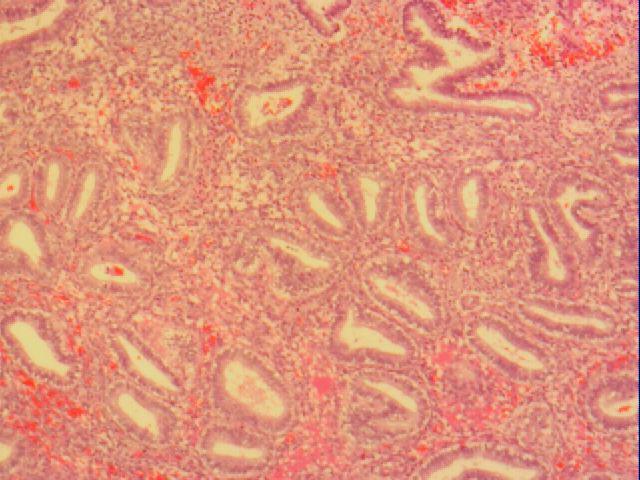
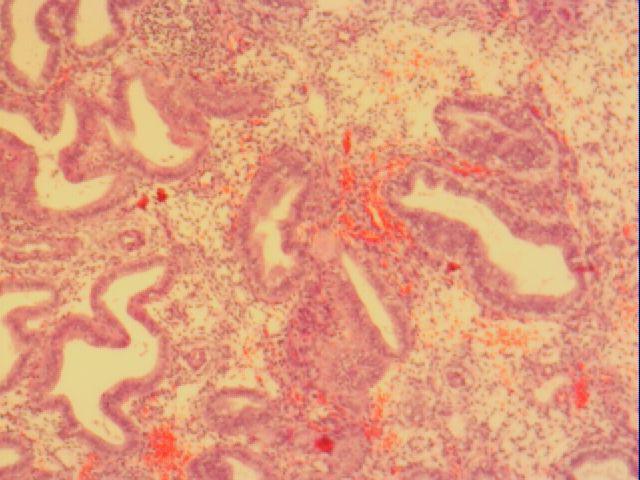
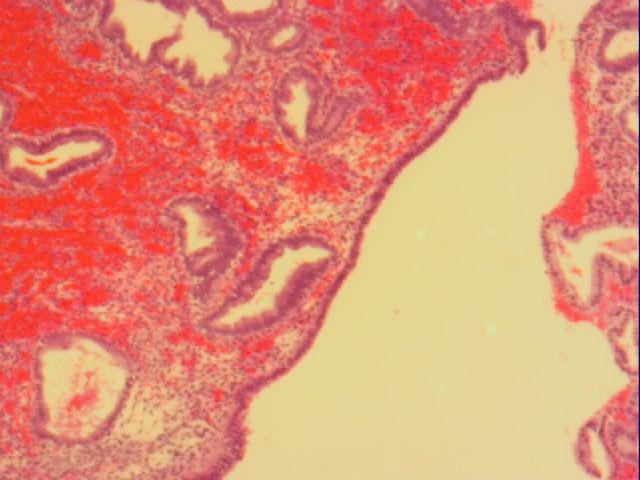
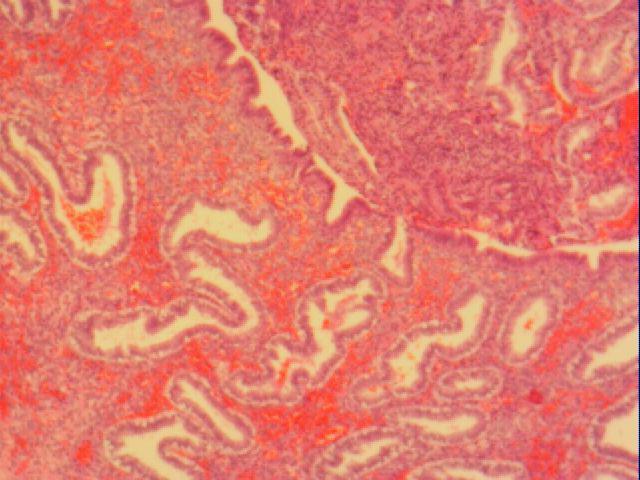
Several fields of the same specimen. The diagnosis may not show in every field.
Endometrium, H&E.
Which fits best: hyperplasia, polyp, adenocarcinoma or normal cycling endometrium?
Polyp.